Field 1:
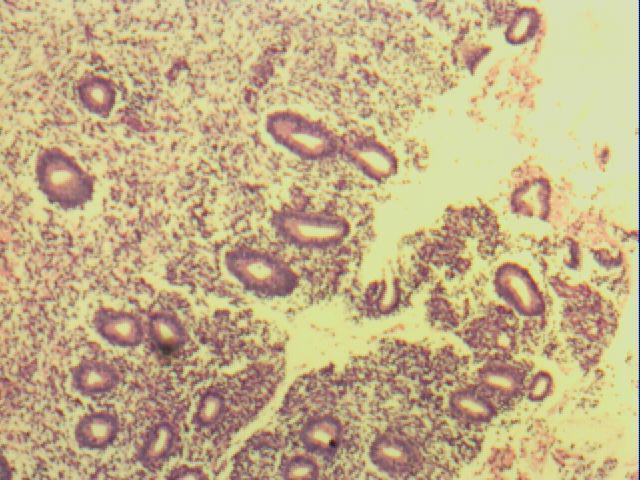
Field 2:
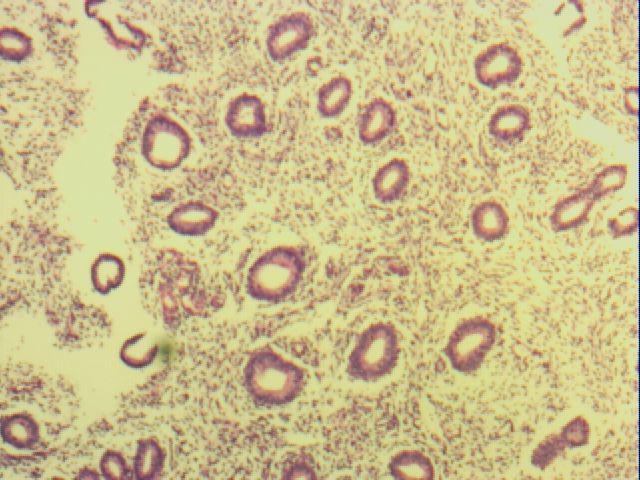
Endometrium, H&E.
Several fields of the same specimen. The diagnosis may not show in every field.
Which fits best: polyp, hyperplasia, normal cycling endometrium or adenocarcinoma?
Normal cycling endometrium.
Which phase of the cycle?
Proliferative.